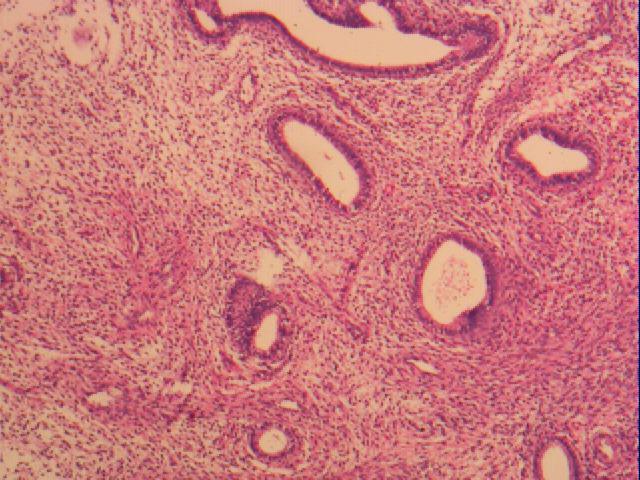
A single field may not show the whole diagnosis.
Endometrial tissue, hematoxylin and eosin.
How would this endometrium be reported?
Proliferative-phase endometrium.